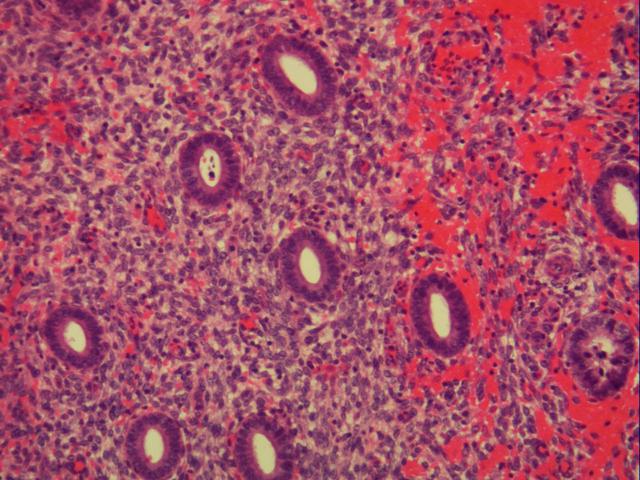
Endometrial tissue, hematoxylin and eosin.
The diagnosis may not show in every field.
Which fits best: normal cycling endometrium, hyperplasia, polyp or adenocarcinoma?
Normal cycling endometrium.
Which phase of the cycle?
Proliferative.